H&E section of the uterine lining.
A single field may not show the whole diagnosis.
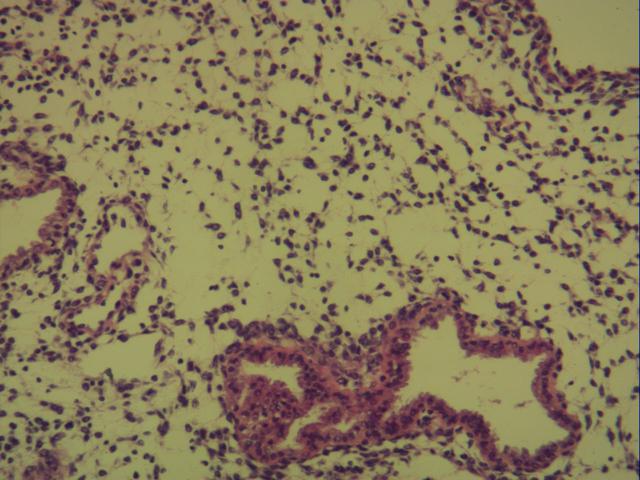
The findings are those of secretory-phase endometrium.